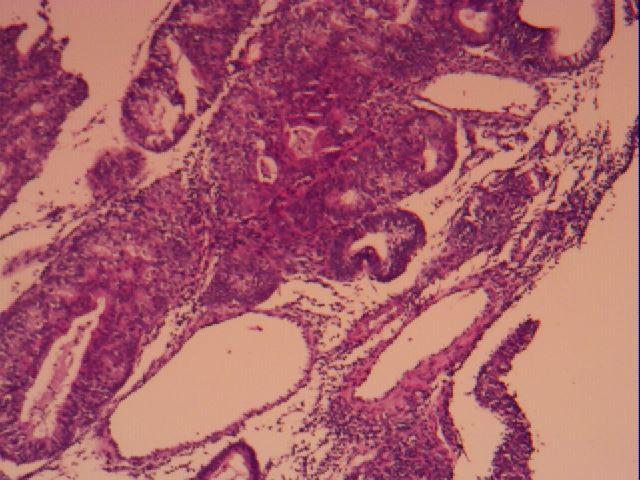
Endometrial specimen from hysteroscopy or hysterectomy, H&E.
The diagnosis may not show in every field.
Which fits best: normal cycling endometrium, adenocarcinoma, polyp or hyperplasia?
Hyperplasia.
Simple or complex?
Complex.